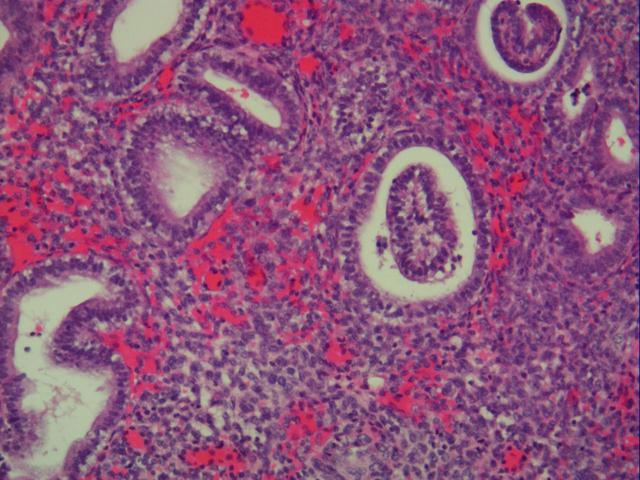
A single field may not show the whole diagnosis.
Endometrial tissue, hematoxylin and eosin.
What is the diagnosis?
Normal endometrium, secretory (luteal) phase.